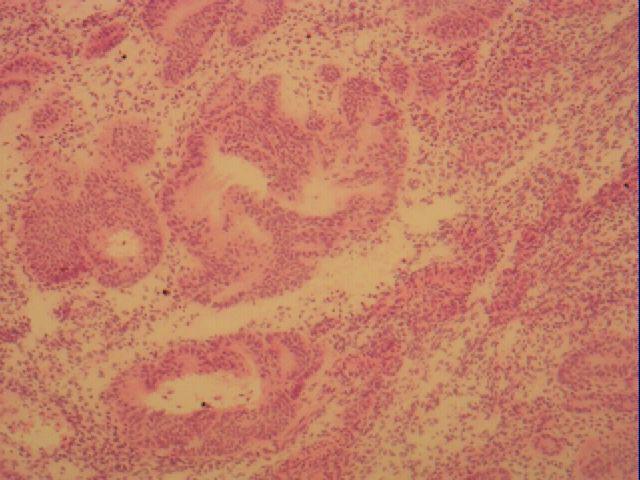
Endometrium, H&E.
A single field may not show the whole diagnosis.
The findings are those of complex endometrial hyperplasia.